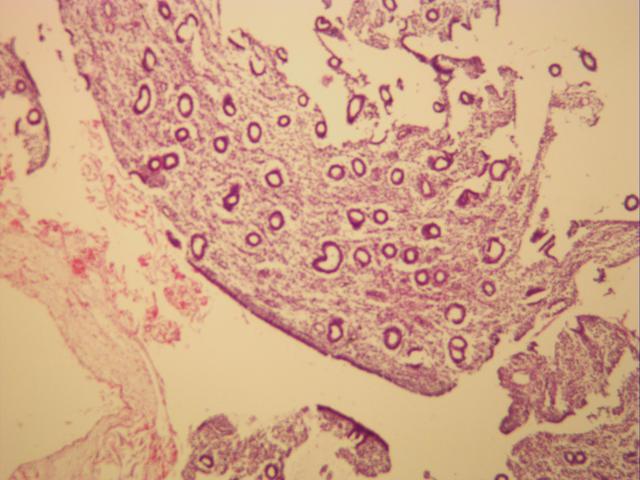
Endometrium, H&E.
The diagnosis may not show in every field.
Diagnosis: normal proliferative endometrium.